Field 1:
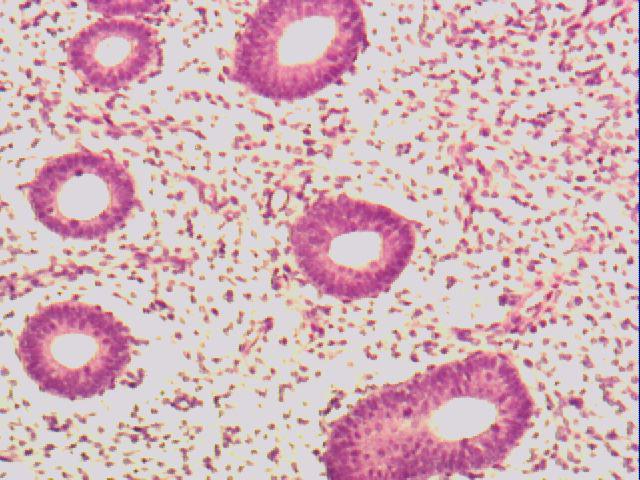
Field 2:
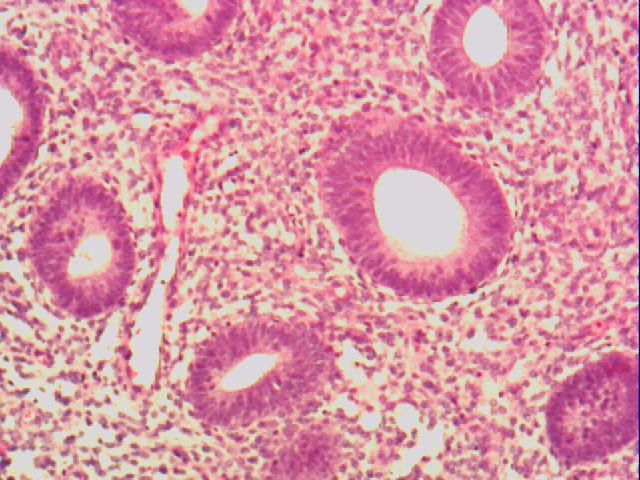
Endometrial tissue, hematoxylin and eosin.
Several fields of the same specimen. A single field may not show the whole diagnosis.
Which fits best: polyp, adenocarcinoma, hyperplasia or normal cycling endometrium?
Normal cycling endometrium.
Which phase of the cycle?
Proliferative.